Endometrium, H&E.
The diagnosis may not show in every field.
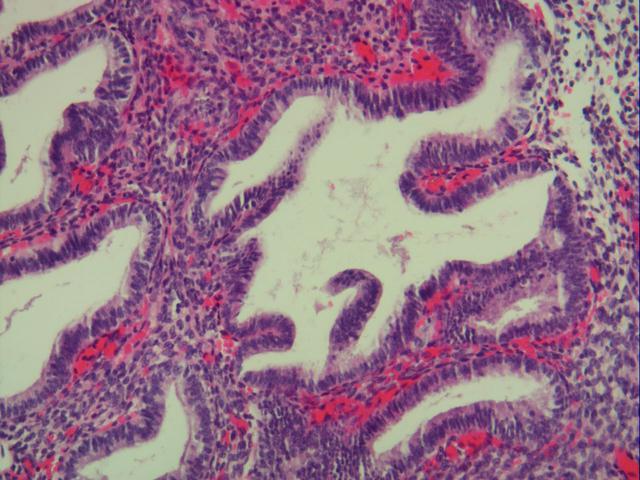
The tissue shows normal secretory endometrium.